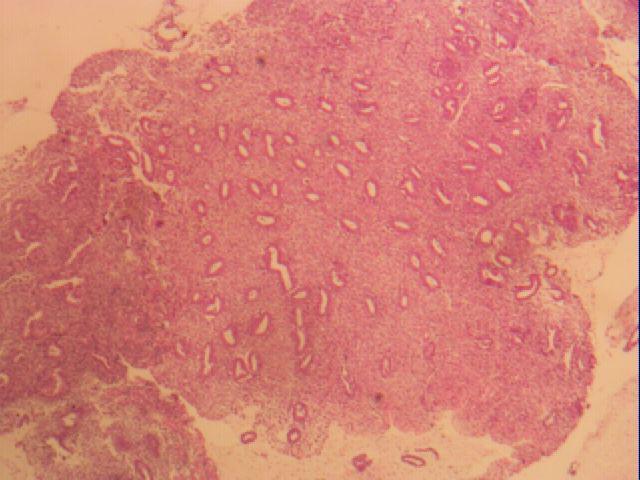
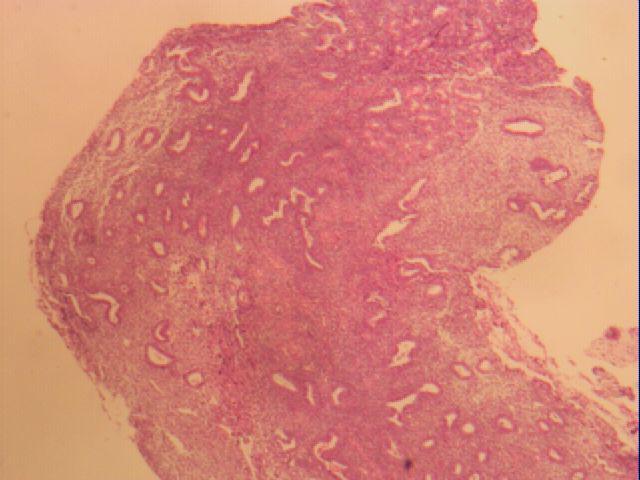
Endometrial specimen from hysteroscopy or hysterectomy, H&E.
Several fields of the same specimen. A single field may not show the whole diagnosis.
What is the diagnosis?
Endometrial polyp.